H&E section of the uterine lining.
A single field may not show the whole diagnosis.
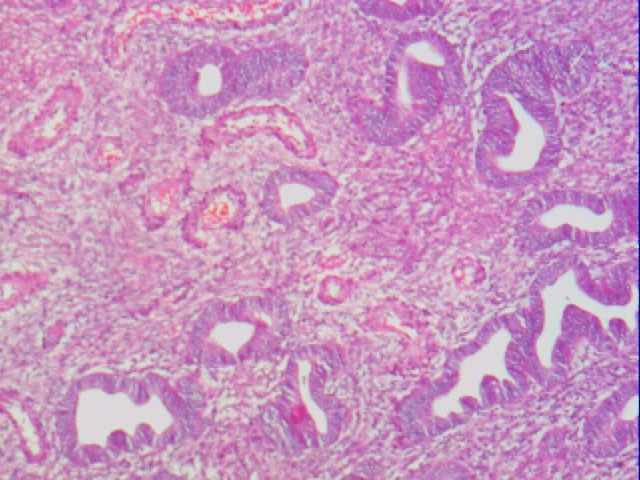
The tissue shows an endometrial polyp.